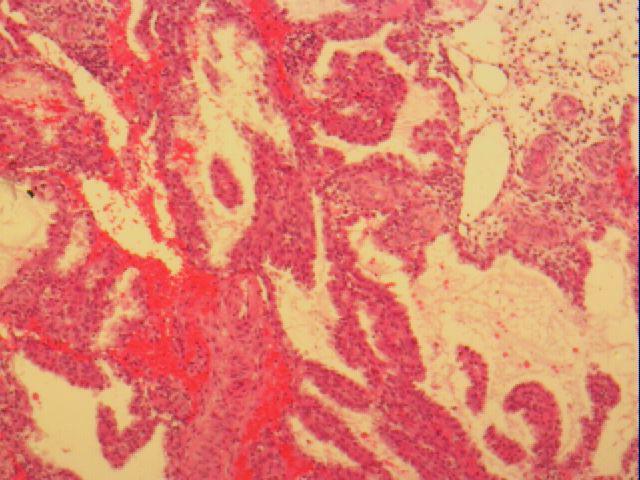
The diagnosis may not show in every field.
Endometrial specimen from hysteroscopy or hysterectomy, H&E.
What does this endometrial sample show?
Normal endometrium, secretory (luteal) phase.